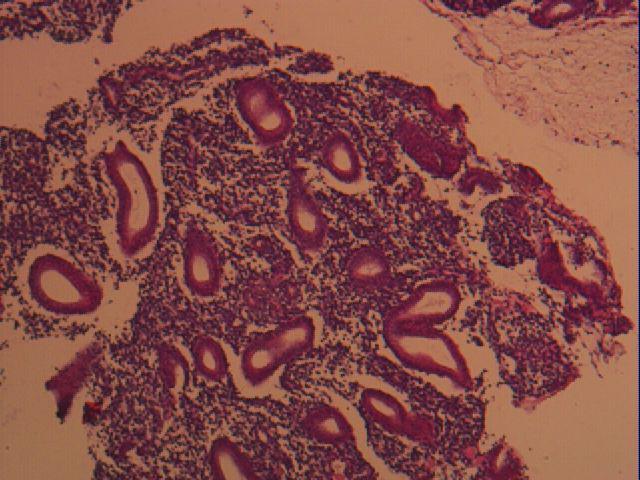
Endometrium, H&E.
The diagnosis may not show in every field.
Impression: normal endometrium, proliferative (follicular) phase.